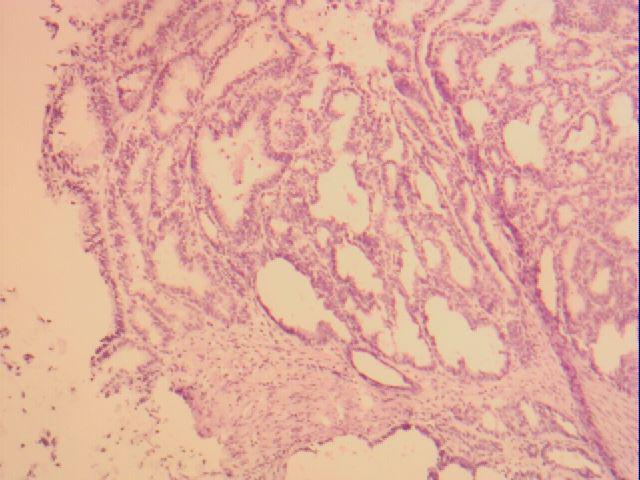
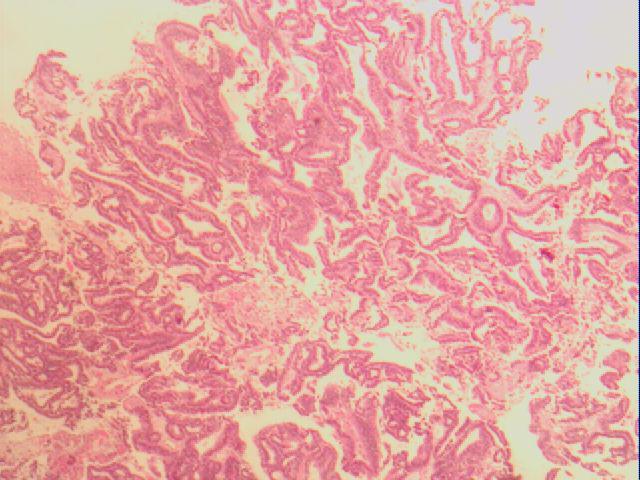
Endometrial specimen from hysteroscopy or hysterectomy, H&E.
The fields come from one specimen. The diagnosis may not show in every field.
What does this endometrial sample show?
Adenocarcinoma of the endometrium.